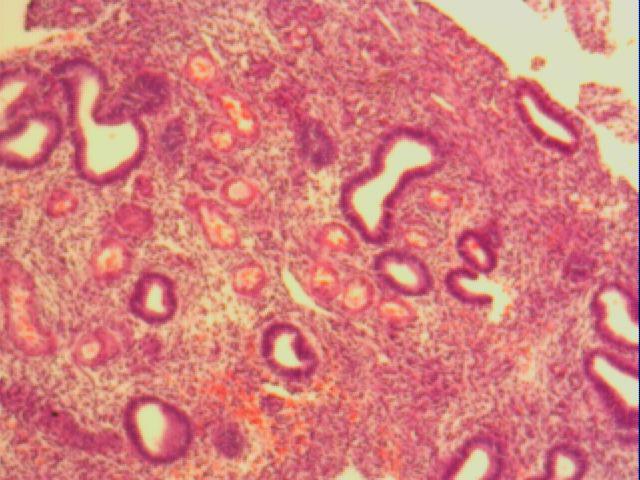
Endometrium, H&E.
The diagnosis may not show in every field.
Diagnosis: endometrial polyp.